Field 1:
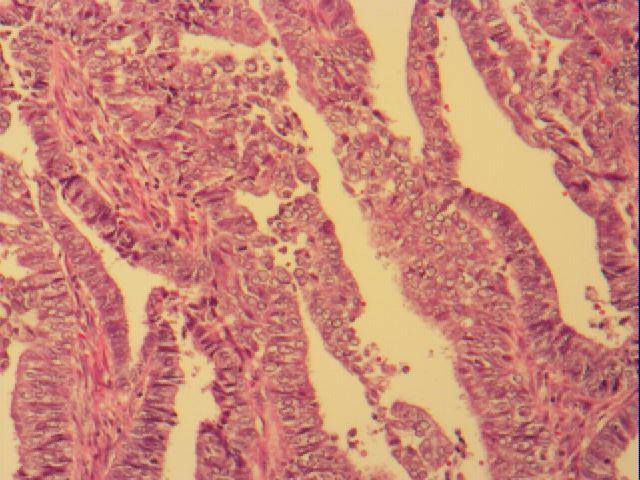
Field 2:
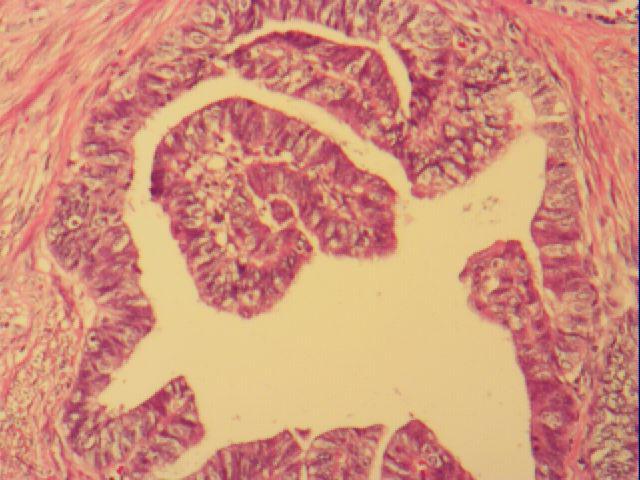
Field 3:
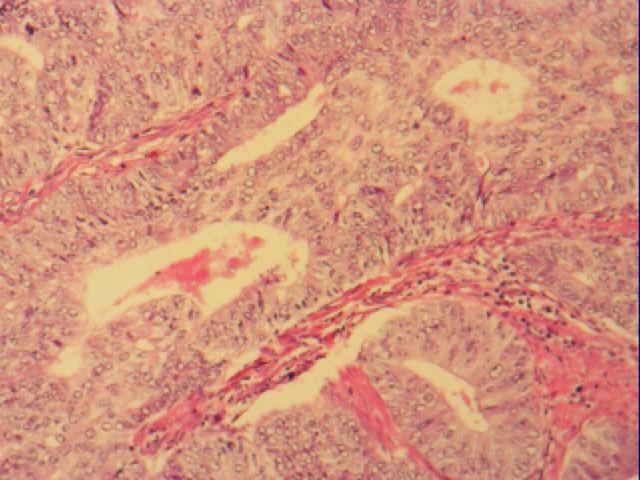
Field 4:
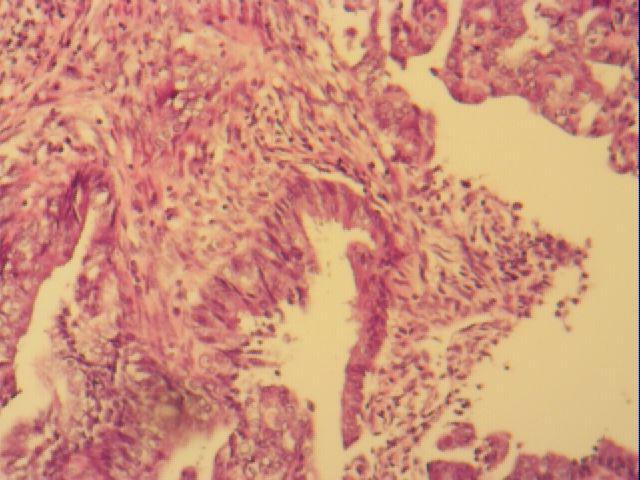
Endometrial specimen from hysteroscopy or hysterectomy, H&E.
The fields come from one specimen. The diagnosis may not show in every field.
Diagnosis: endometrial adenocarcinoma.